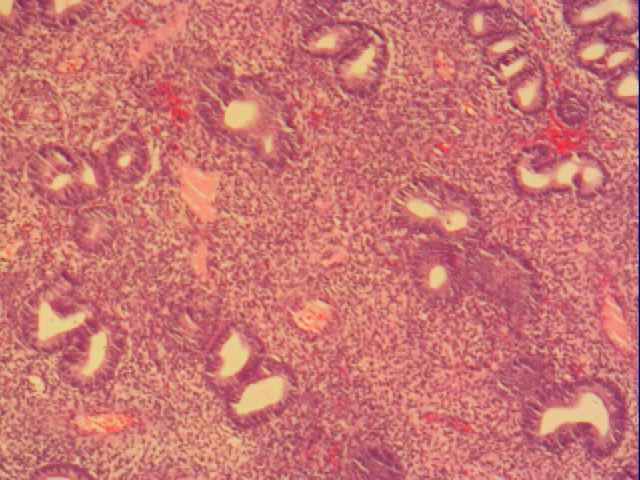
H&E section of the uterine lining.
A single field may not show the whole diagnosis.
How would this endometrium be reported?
Benign endometrial polyp.